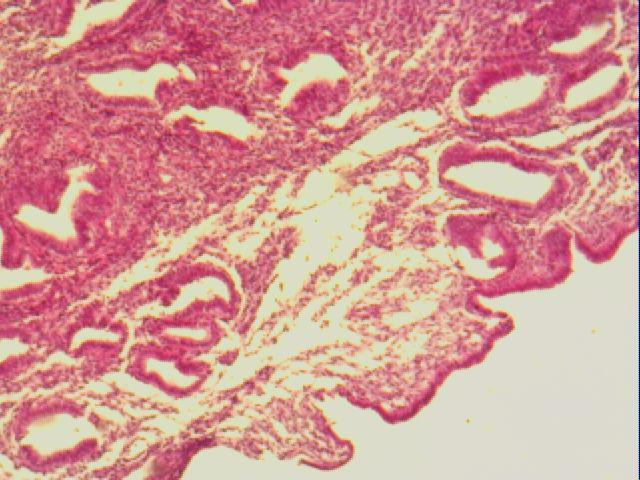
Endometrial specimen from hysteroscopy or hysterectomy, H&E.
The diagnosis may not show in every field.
Impression: normal endometrium, proliferative (follicular) phase.